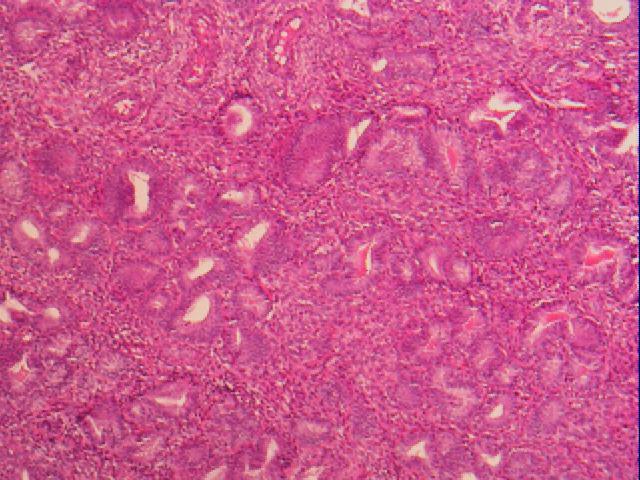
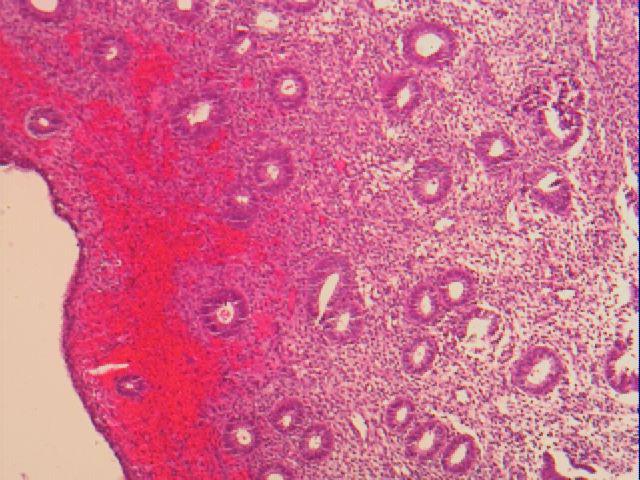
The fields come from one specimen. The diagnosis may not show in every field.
Endometrium, H&E.
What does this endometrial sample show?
Endometrial polyp.